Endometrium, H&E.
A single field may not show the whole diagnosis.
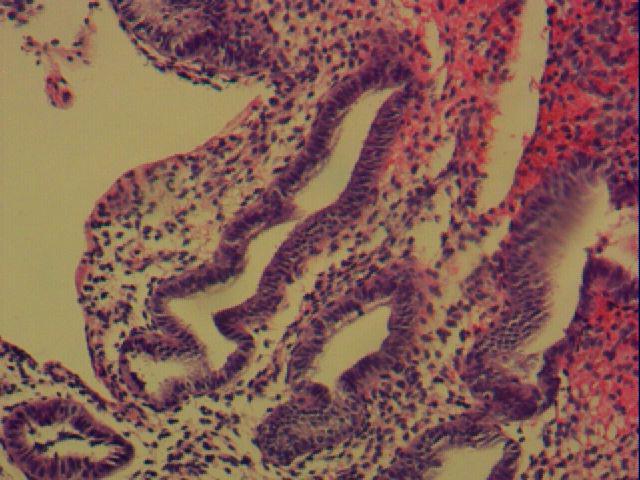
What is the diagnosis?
Normal endometrium, proliferative (follicular) phase.